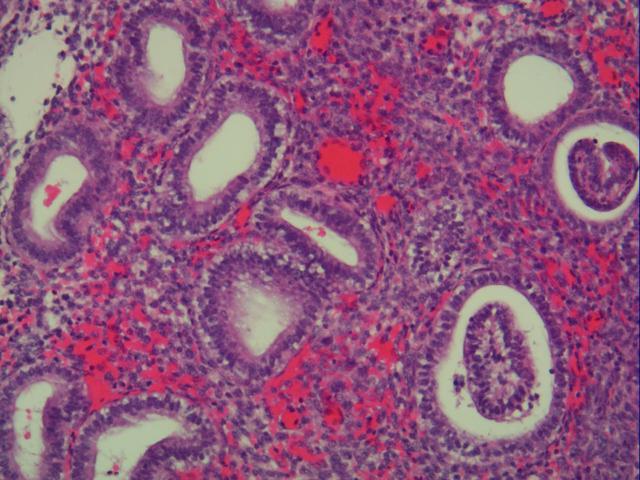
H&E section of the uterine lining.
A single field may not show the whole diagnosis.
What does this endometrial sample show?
Normal secretory endometrium.